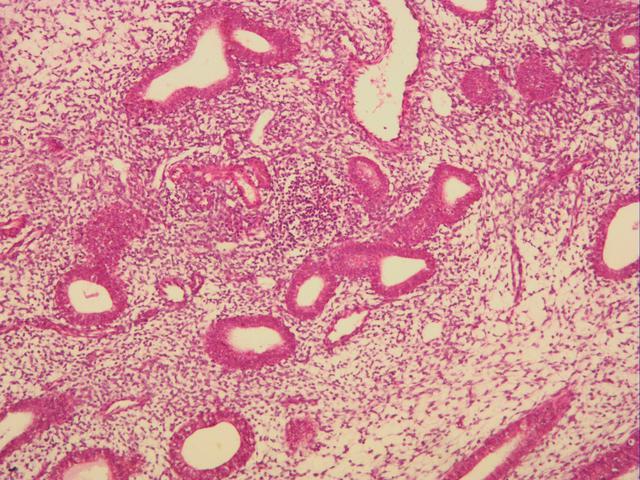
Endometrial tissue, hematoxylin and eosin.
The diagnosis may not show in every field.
Impression: proliferative-phase endometrium.